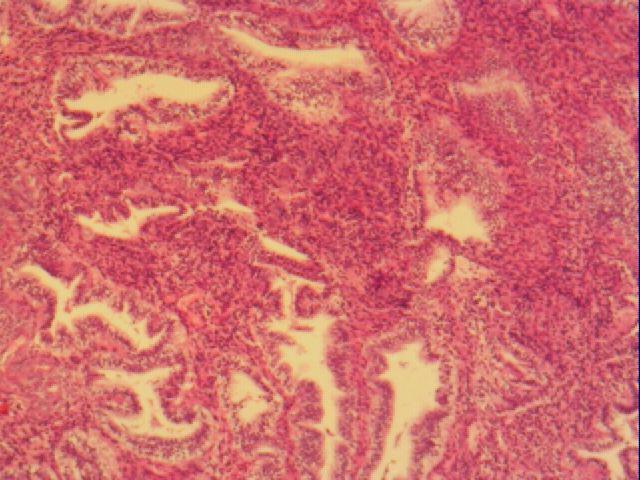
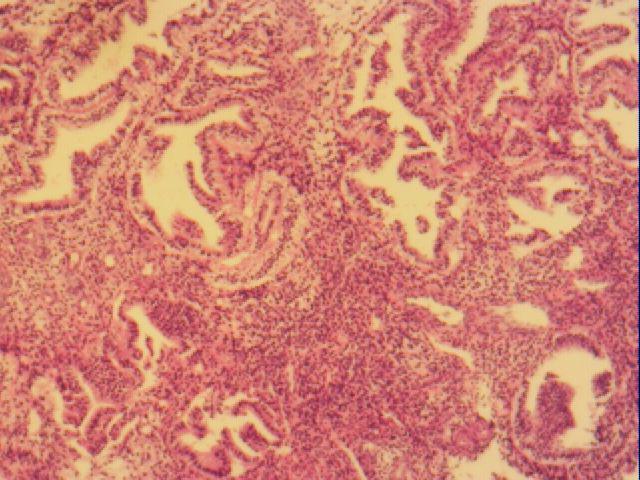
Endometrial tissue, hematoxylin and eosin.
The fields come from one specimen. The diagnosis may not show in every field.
The tissue shows normal secretory endometrium.